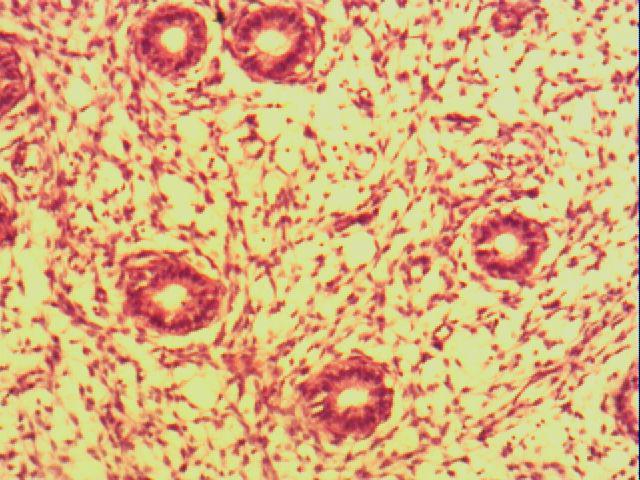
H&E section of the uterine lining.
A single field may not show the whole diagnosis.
Impression: normal endometrium, proliferative (follicular) phase.